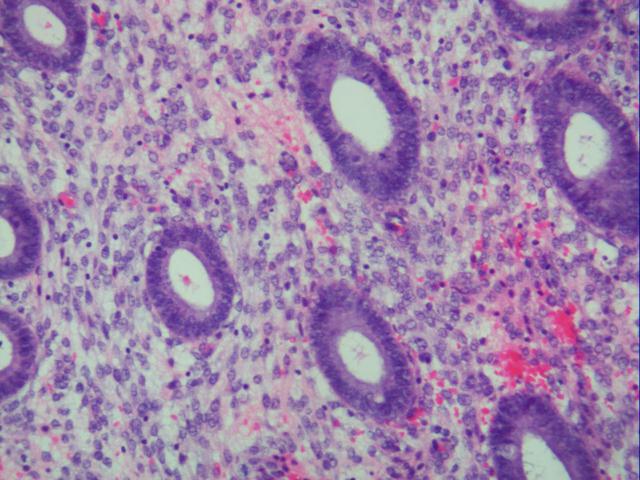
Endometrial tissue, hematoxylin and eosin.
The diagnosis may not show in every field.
The tissue shows proliferative-phase endometrium.